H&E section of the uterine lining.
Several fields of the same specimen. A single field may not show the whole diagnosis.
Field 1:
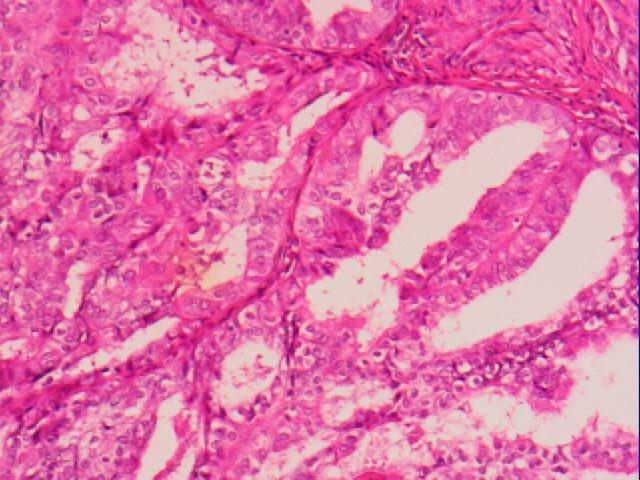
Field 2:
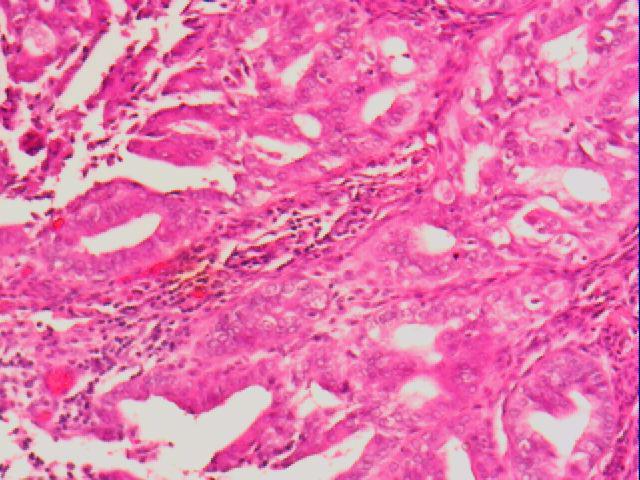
Diagnosis: endometrial adenocarcinoma.